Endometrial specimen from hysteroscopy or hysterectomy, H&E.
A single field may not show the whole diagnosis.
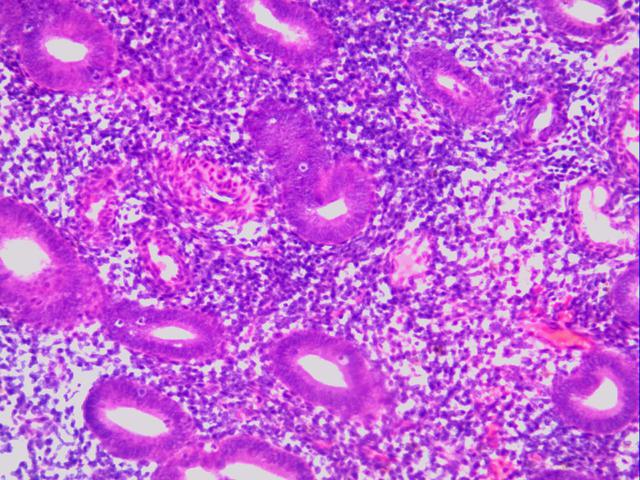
The findings are those of a benign endometrial polyp.